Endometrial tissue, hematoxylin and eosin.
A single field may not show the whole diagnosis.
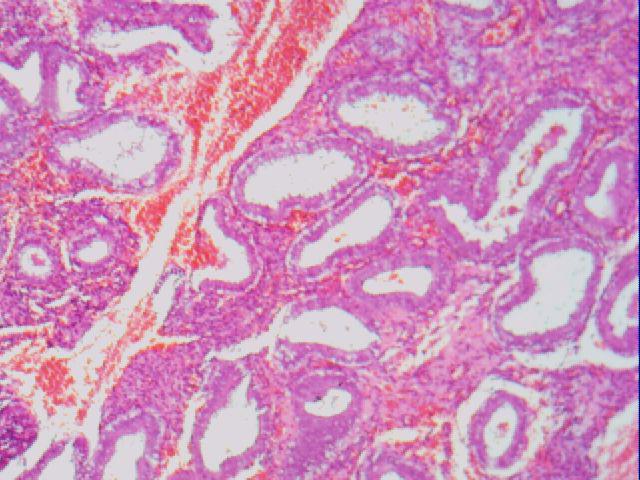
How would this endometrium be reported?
Normal endometrium, secretory (luteal) phase.